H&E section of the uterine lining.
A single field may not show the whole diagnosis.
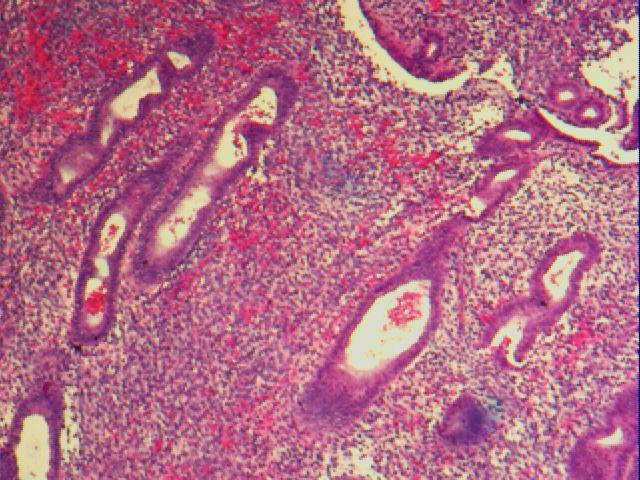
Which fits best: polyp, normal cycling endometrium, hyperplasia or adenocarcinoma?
Normal cycling endometrium.
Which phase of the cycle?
Secretory.